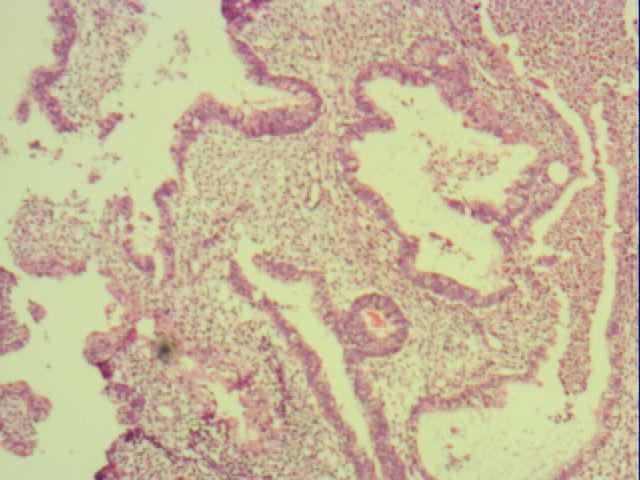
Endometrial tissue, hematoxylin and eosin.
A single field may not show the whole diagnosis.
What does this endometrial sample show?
Complex endometrial hyperplasia.